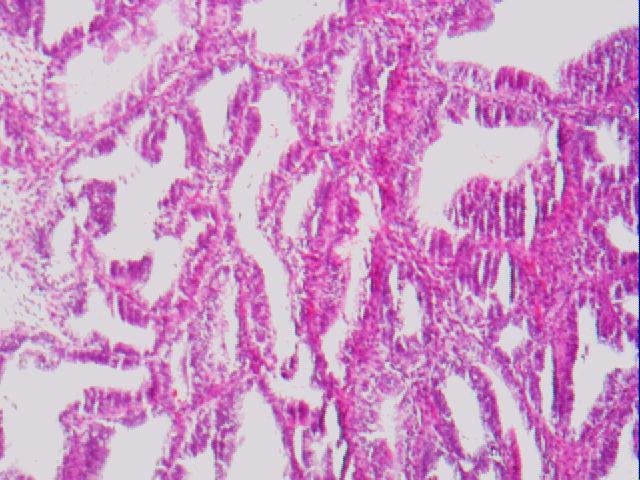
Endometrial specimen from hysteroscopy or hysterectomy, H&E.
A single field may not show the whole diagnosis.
Impression: endometrial hyperplasia, complex pattern.